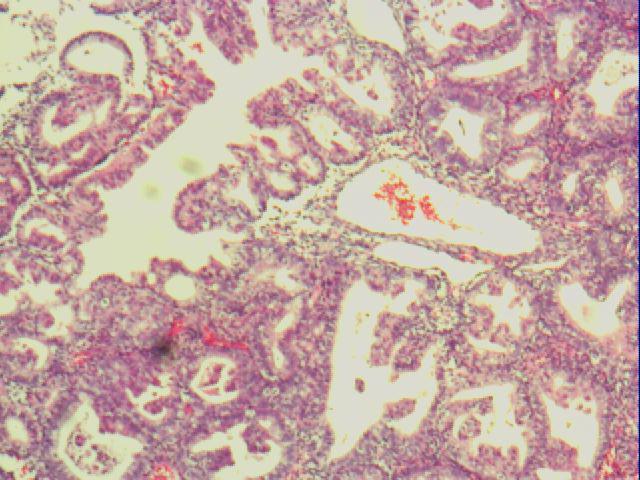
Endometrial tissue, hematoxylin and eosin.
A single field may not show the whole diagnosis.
Diagnosis: endometrial hyperplasia, complex pattern.